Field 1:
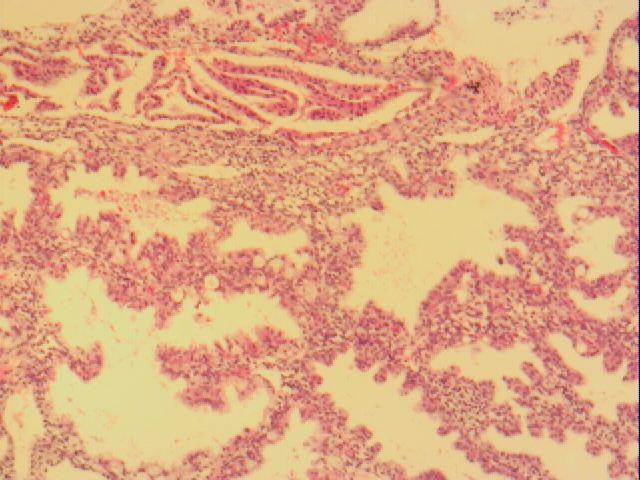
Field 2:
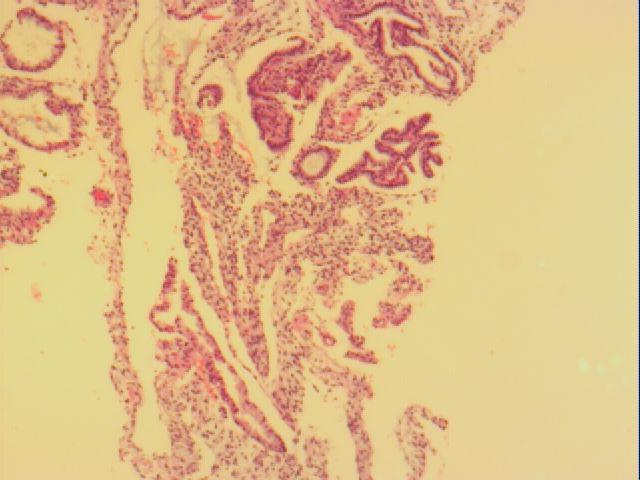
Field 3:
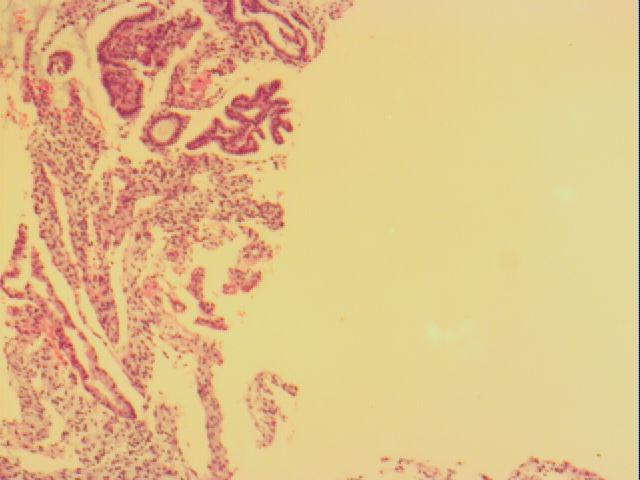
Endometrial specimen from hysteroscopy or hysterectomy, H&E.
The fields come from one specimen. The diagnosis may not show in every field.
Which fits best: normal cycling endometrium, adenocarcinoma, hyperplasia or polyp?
Normal cycling endometrium.
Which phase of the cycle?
Secretory.